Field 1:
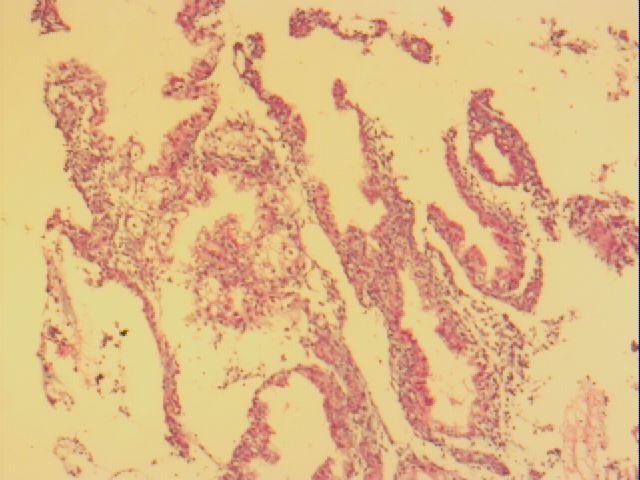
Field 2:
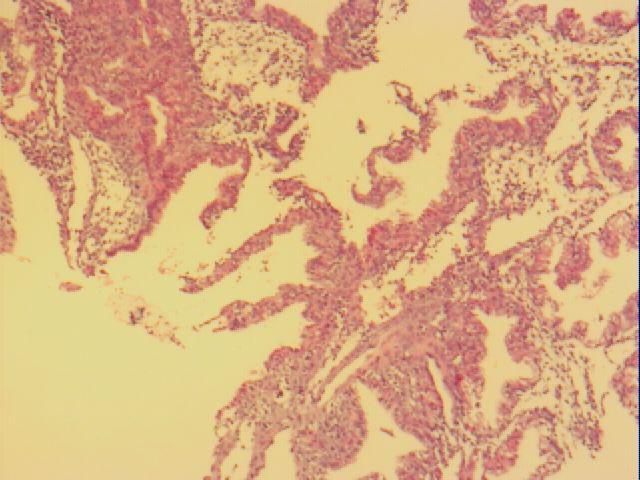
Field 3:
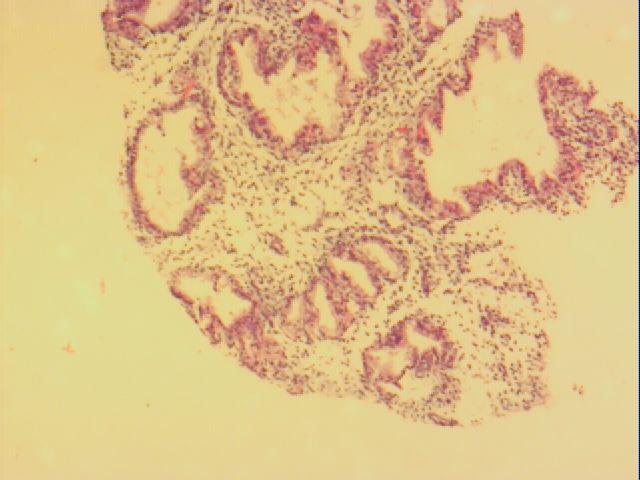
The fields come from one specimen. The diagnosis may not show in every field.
Endometrial specimen from hysteroscopy or hysterectomy, H&E.
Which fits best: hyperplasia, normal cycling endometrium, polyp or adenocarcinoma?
Normal cycling endometrium.
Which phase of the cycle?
Secretory.